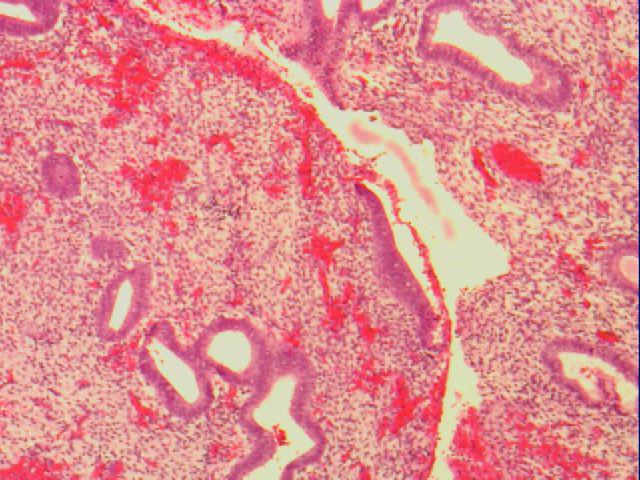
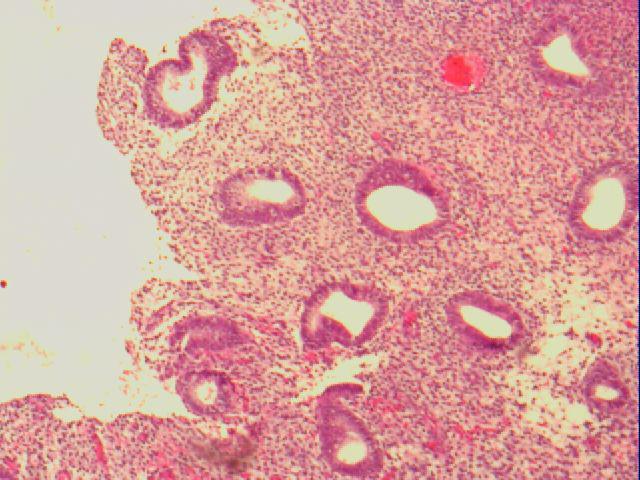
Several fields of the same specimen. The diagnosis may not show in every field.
H&E section of the uterine lining.
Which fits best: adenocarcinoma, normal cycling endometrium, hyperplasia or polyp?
Normal cycling endometrium.
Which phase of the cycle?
Proliferative.